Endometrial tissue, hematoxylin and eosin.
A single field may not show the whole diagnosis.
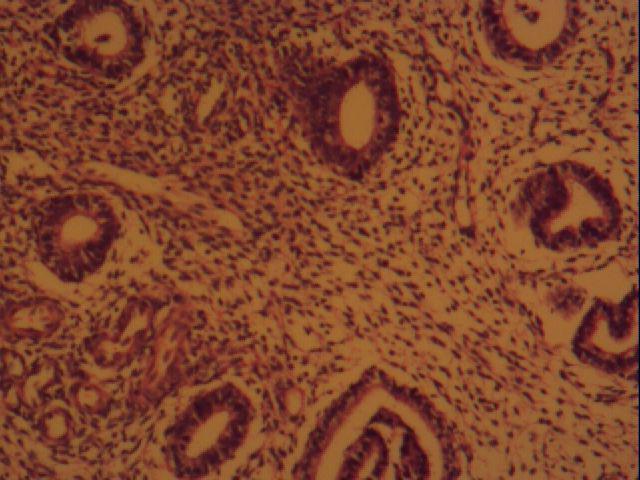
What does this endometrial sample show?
Normal proliferative endometrium.